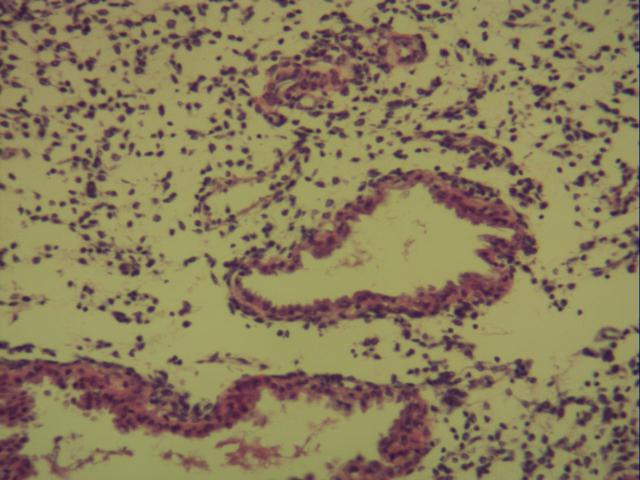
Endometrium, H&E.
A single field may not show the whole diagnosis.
The findings are those of normal secretory endometrium.